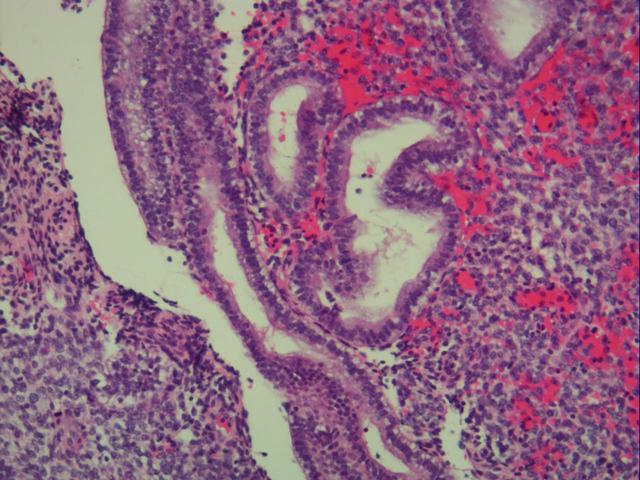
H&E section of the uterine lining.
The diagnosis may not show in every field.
The tissue shows normal endometrium, secretory (luteal) phase.